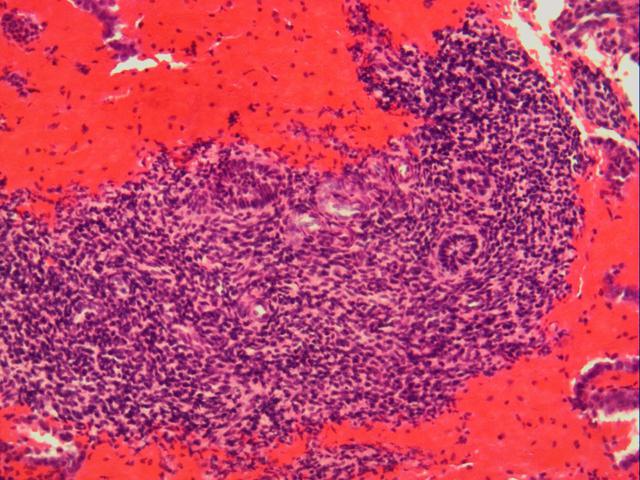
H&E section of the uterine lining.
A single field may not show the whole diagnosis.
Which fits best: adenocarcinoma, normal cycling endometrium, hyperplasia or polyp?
Polyp.